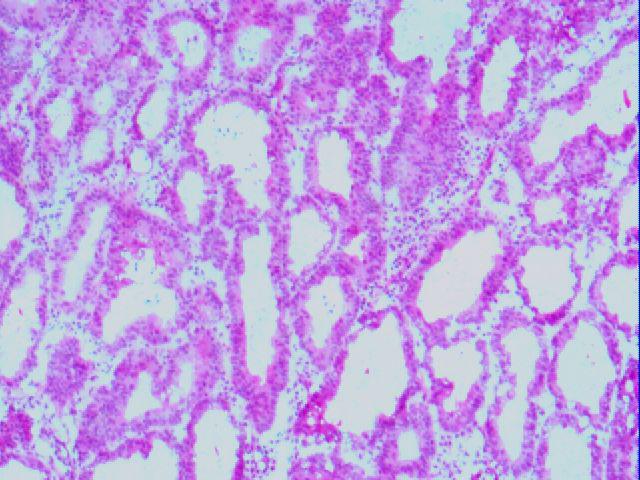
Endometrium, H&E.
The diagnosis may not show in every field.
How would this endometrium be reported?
Complex endometrial hyperplasia.